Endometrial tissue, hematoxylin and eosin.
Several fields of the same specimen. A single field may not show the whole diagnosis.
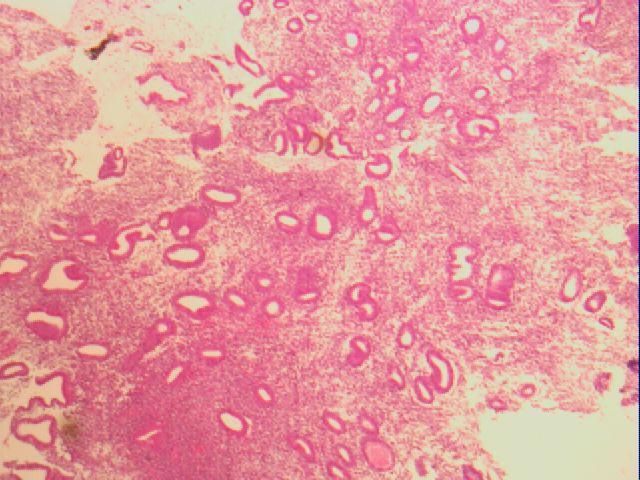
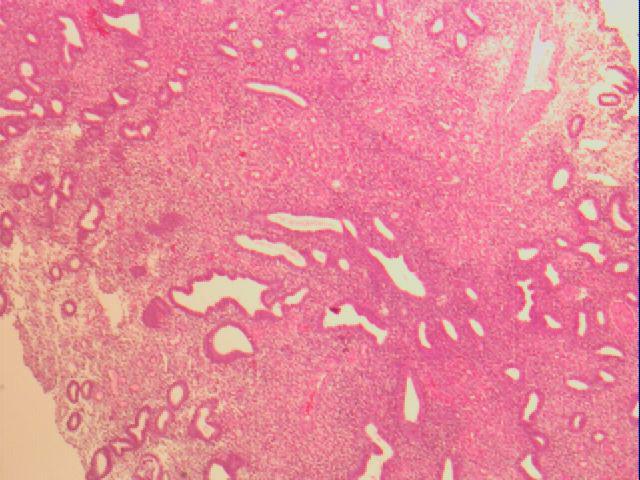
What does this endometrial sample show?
Normal proliferative endometrium.